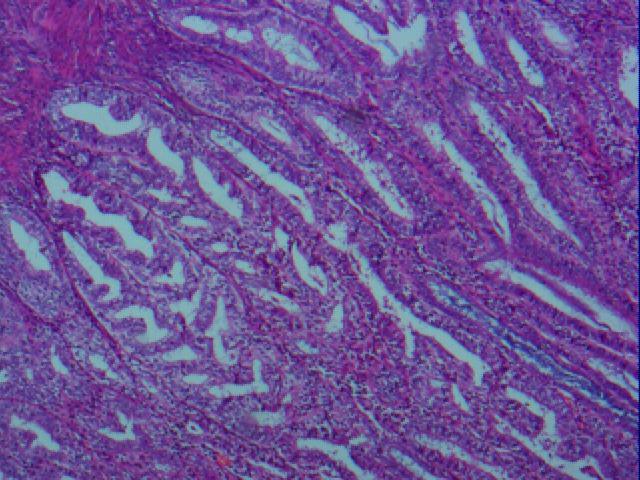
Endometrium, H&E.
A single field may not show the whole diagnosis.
Impression: endometrial adenocarcinoma.